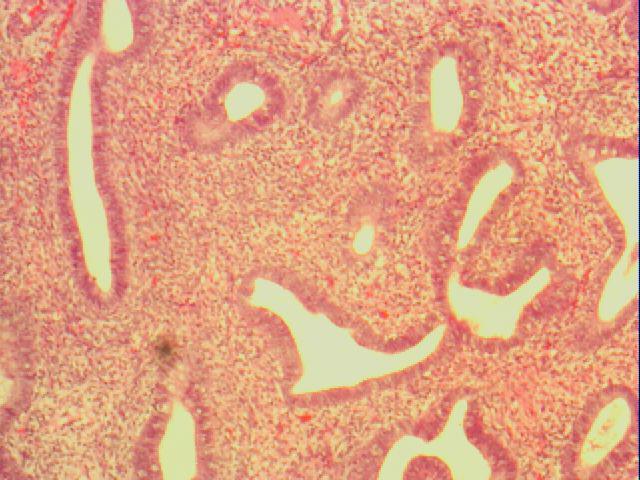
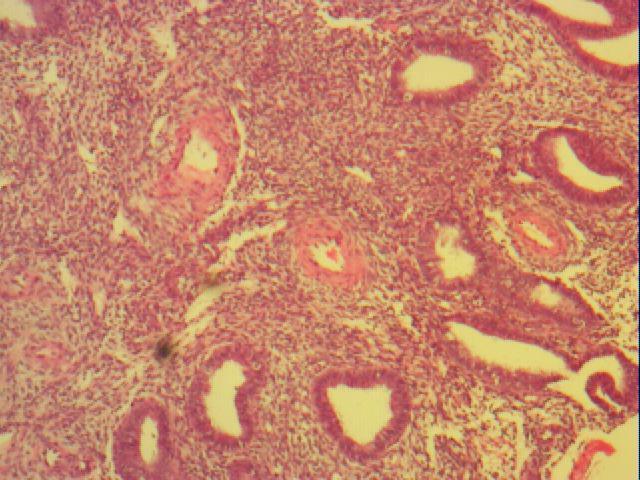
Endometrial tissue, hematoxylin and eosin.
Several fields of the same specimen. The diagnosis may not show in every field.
Diagnosis: benign endometrial polyp.